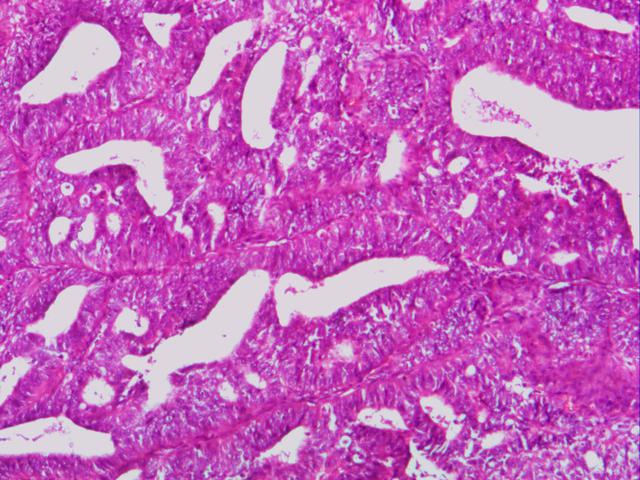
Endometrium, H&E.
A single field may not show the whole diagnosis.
Impression: endometrial adenocarcinoma.